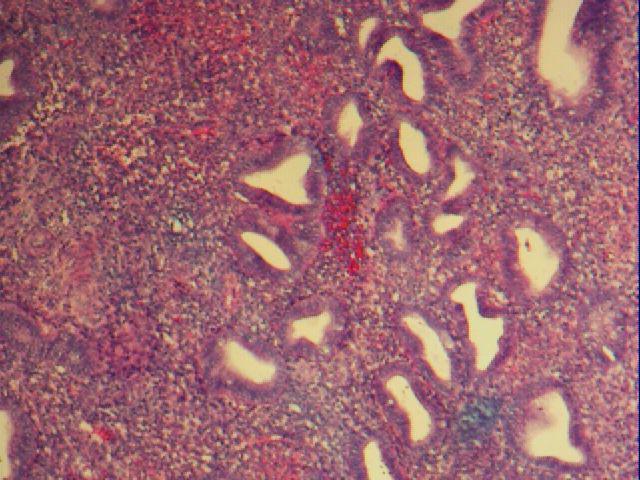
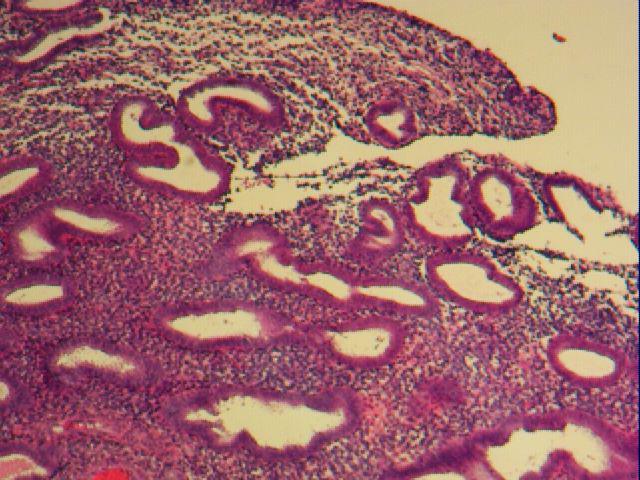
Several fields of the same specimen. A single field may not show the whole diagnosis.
H&E section of the uterine lining.
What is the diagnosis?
Proliferative-phase endometrium.